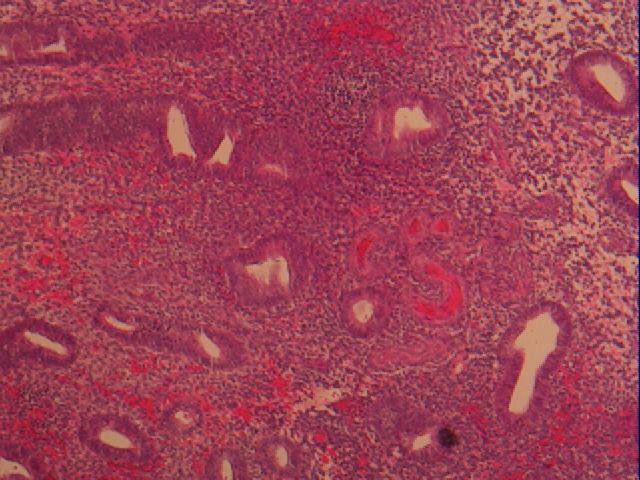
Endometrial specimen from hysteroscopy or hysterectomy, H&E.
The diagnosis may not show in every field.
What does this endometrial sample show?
Normal endometrium, proliferative (follicular) phase.